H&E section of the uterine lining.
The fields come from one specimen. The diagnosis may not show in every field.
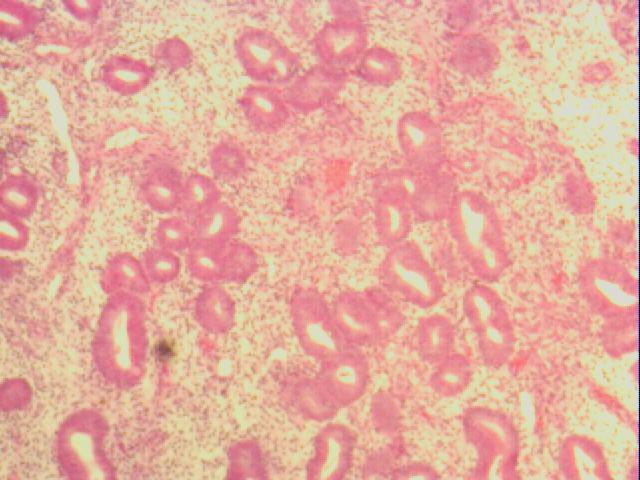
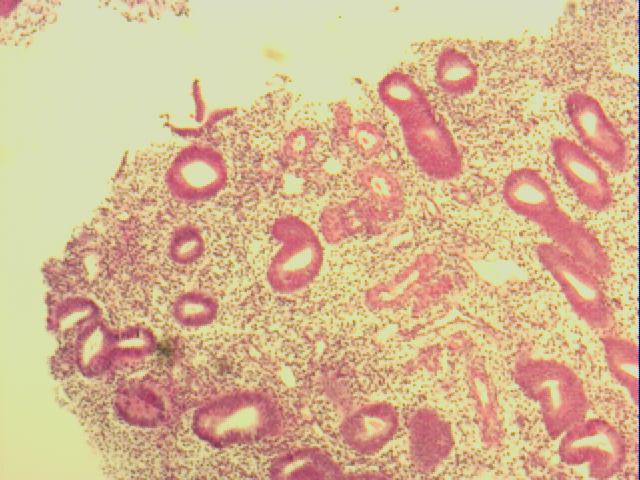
Diagnosis: normal endometrium, proliferative (follicular) phase.